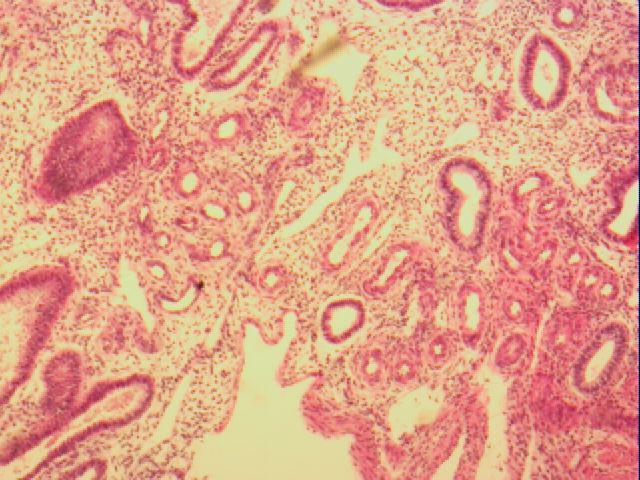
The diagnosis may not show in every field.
H&E section of the uterine lining.
Impression: normal secretory endometrium.